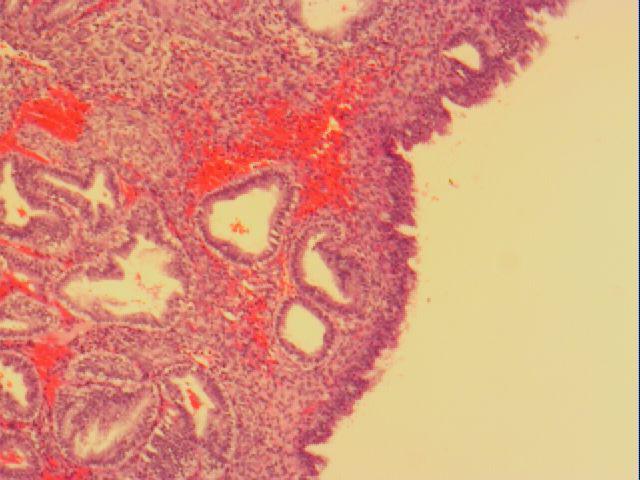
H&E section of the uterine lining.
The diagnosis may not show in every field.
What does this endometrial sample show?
Benign endometrial polyp.